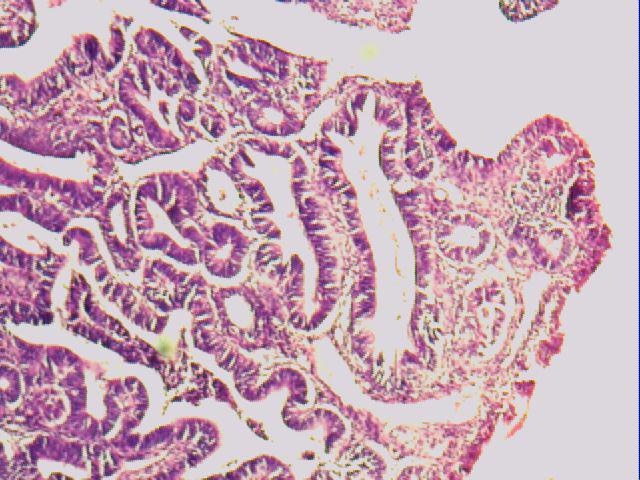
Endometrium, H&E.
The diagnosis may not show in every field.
Impression: endometrial hyperplasia, complex pattern.